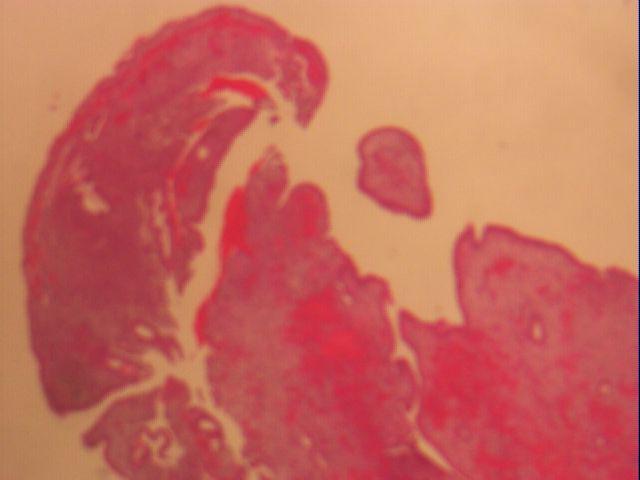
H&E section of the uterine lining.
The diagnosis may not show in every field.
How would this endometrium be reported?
Benign endometrial polyp.